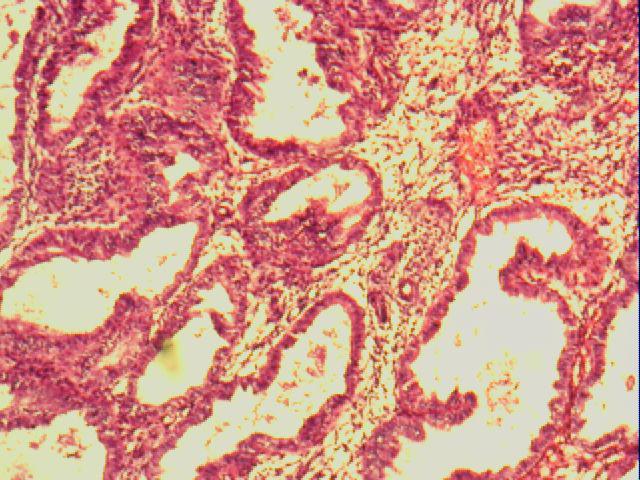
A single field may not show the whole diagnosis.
Endometrial tissue, hematoxylin and eosin.
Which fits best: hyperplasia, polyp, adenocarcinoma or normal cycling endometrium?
Normal cycling endometrium.
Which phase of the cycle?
Secretory.